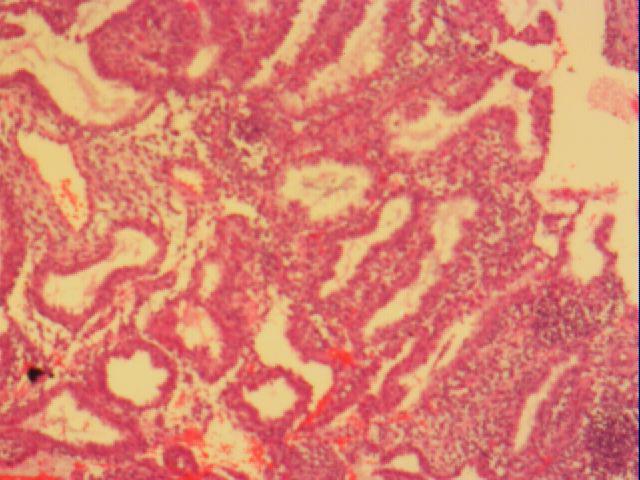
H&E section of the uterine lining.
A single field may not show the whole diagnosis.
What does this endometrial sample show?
Normal secretory endometrium.